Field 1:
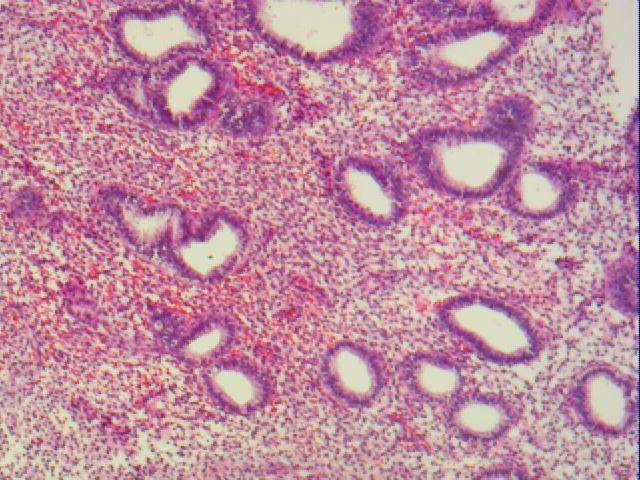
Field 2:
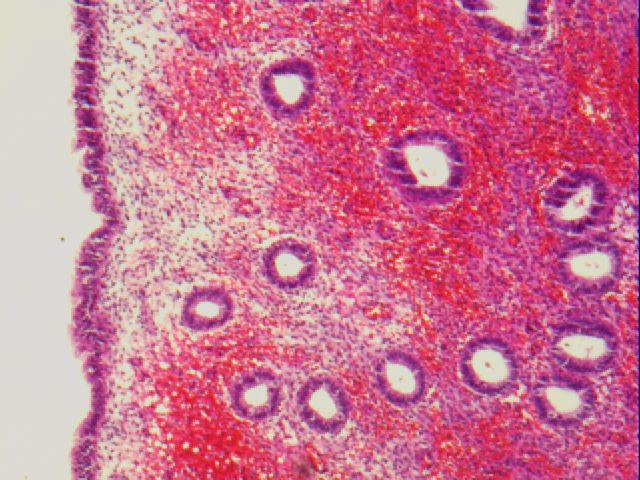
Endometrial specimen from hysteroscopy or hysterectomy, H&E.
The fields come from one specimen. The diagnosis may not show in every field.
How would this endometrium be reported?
Normal endometrium, proliferative (follicular) phase.